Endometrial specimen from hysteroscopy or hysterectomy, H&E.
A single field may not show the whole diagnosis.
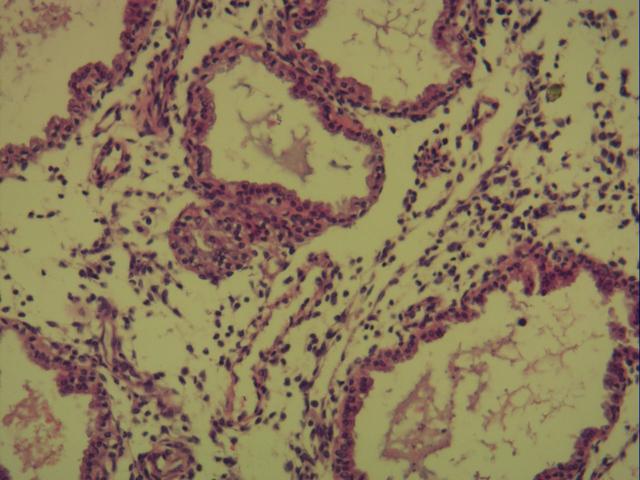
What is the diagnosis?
Normal endometrium, secretory (luteal) phase.